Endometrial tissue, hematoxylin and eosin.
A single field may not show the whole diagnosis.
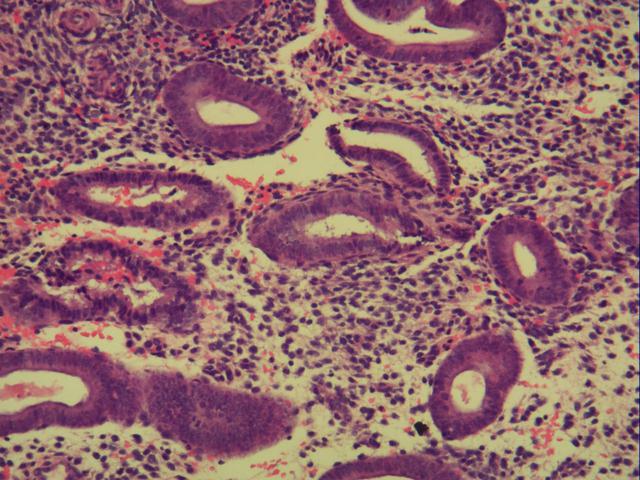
The tissue shows normal endometrium, proliferative (follicular) phase.